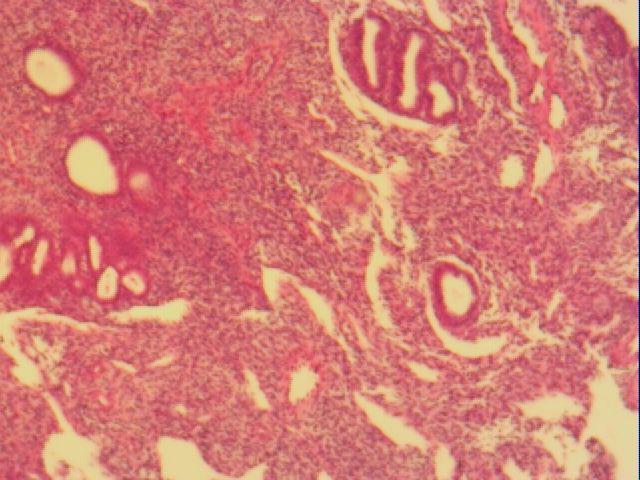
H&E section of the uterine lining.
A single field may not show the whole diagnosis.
Diagnosis: endometrial polyp.